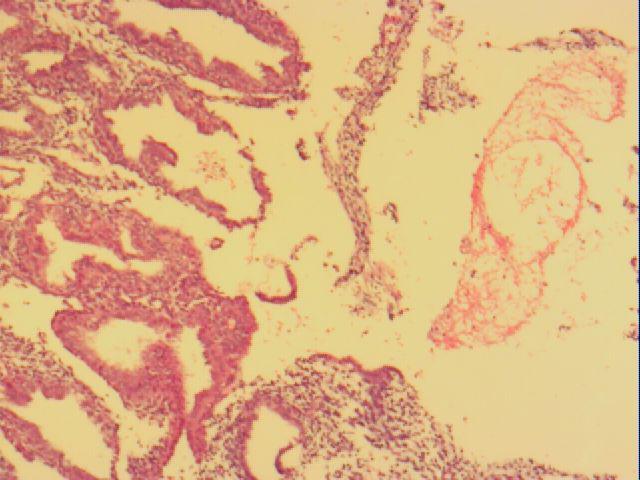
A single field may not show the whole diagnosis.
H&E section of the uterine lining.
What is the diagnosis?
Normal secretory endometrium.